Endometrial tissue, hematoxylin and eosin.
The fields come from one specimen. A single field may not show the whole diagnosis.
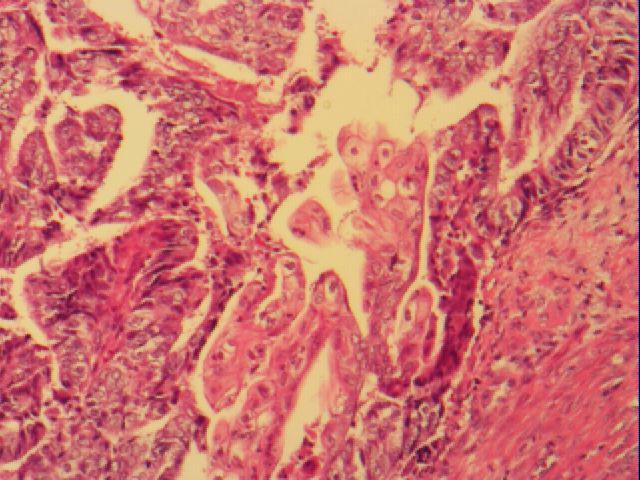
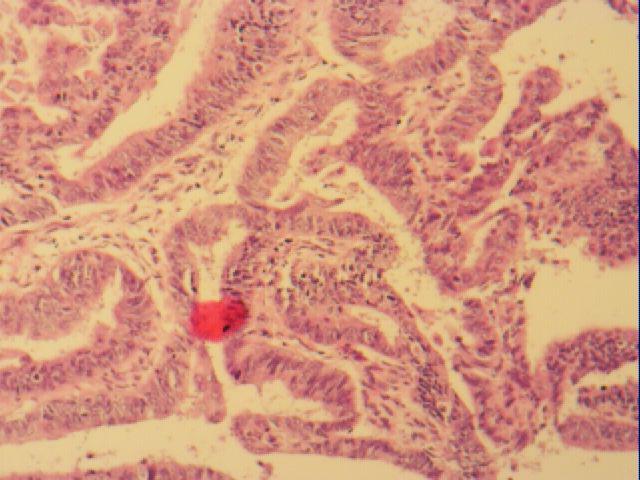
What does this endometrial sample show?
Adenocarcinoma of the endometrium.